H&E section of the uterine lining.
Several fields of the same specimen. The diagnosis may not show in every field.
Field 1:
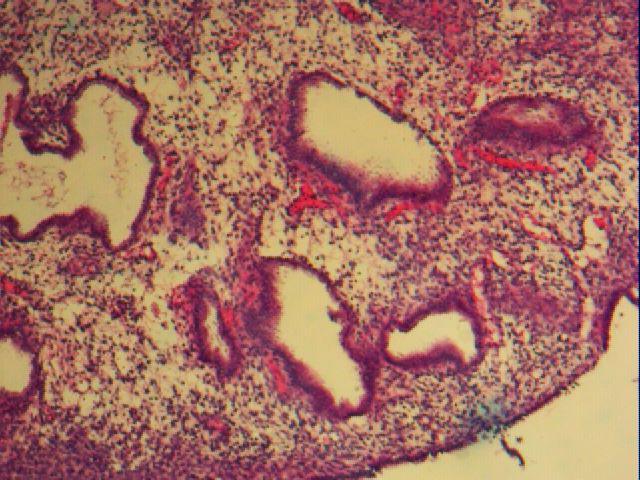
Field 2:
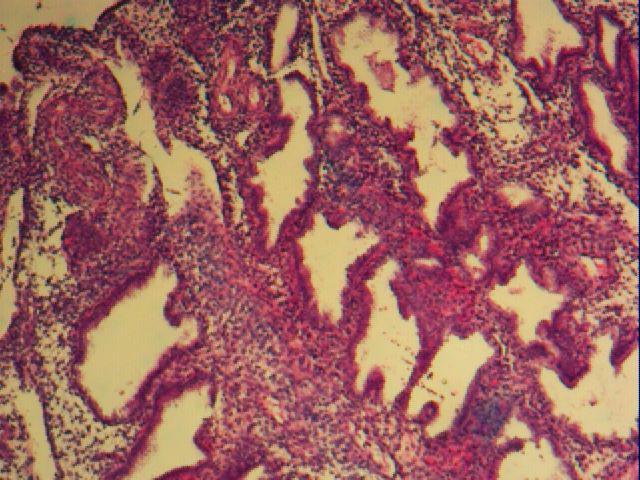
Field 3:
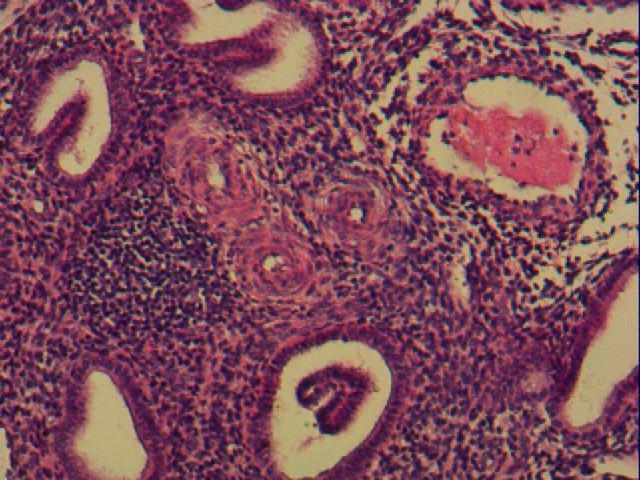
The tissue shows normal secretory endometrium.